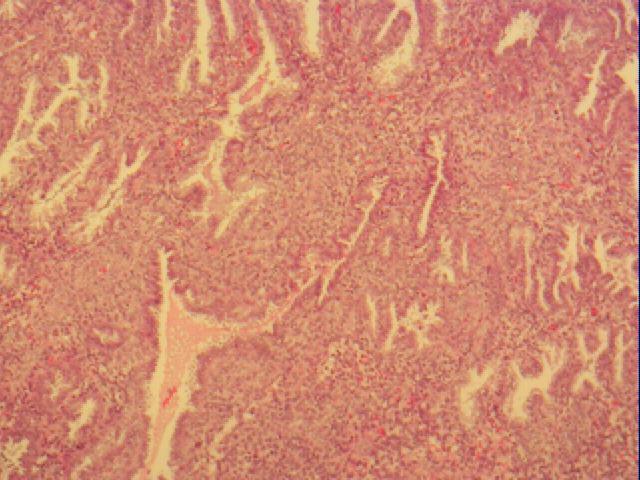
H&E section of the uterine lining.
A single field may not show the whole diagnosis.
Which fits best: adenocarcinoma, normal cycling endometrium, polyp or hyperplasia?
Normal cycling endometrium.
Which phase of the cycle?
Secretory.